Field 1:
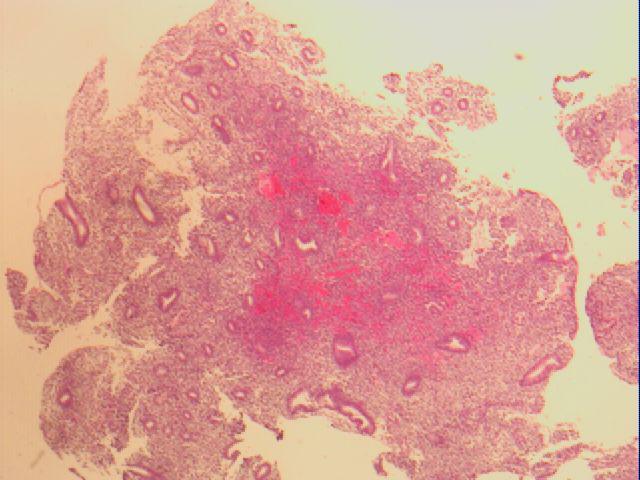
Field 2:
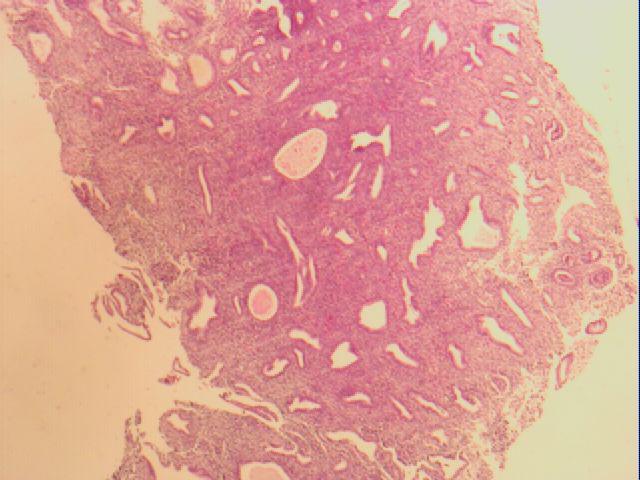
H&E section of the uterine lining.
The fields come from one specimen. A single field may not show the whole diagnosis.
The tissue shows a benign endometrial polyp.